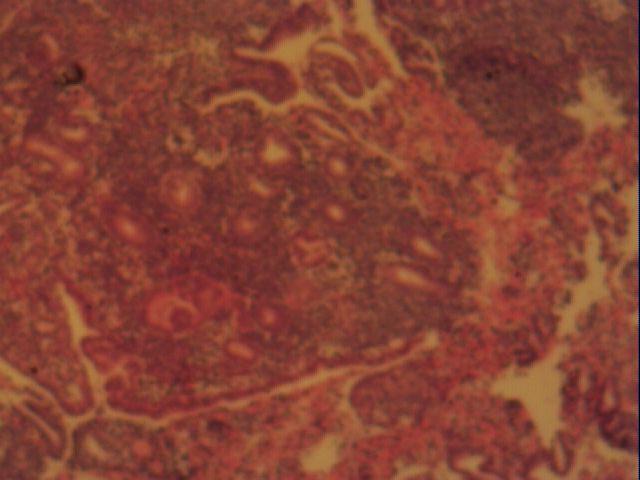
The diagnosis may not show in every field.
Endometrial specimen from hysteroscopy or hysterectomy, H&E.
Diagnosis: normal proliferative endometrium.